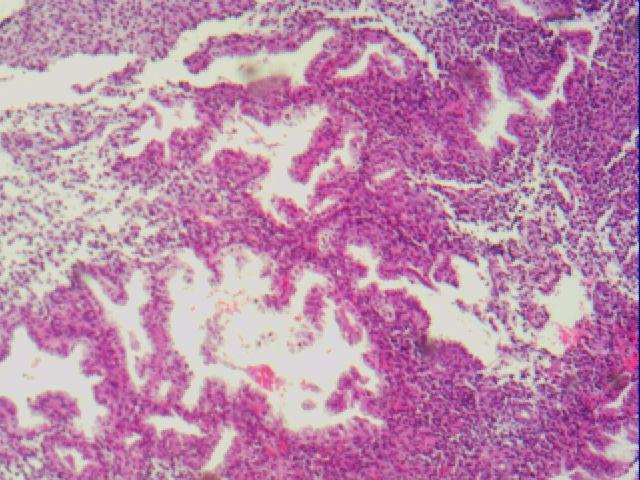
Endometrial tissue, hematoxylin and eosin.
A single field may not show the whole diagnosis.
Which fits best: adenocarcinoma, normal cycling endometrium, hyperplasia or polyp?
Normal cycling endometrium.
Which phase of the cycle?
Secretory.